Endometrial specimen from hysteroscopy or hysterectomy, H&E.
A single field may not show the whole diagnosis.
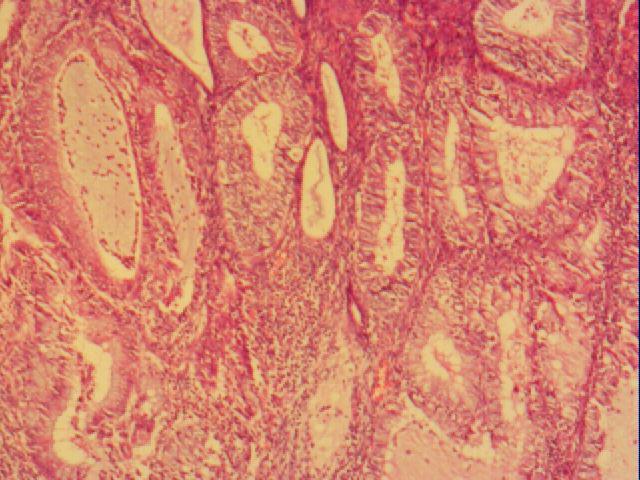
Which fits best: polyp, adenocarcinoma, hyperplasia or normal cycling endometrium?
Adenocarcinoma.